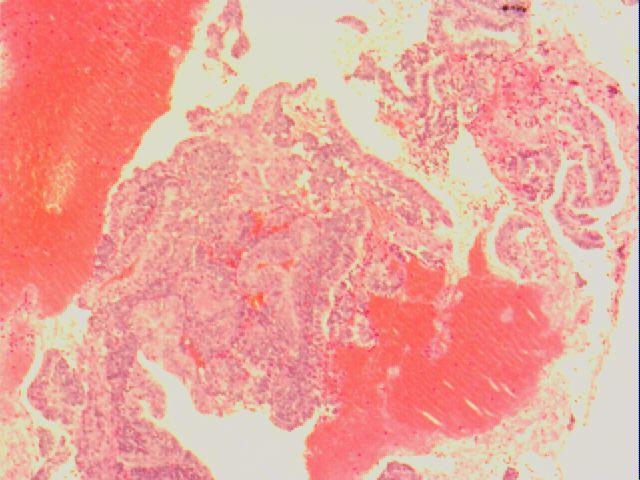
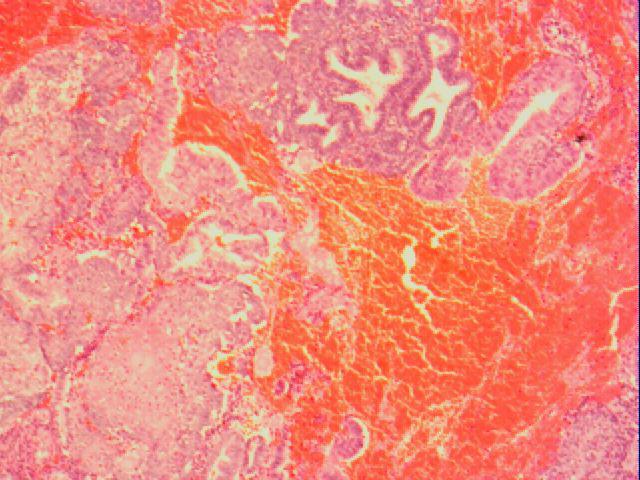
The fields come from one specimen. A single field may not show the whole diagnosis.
Endometrium, H&E.
Diagnosis: endometrial hyperplasia, complex pattern.